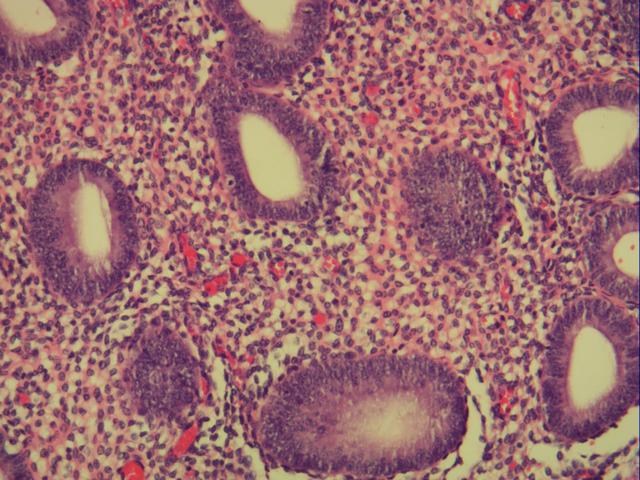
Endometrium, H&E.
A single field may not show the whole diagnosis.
Impression: normal endometrium, proliferative (follicular) phase.